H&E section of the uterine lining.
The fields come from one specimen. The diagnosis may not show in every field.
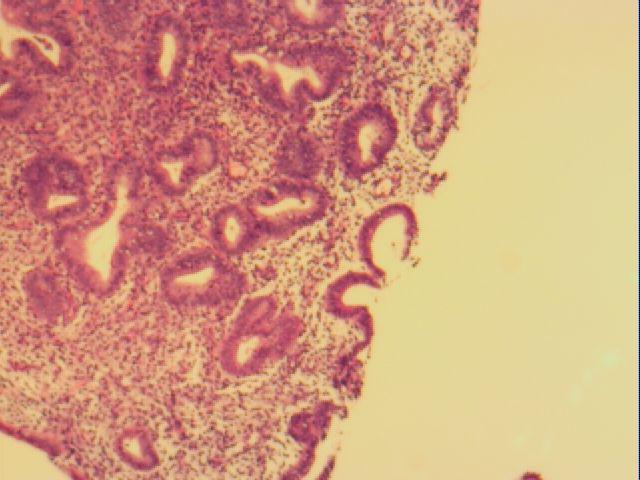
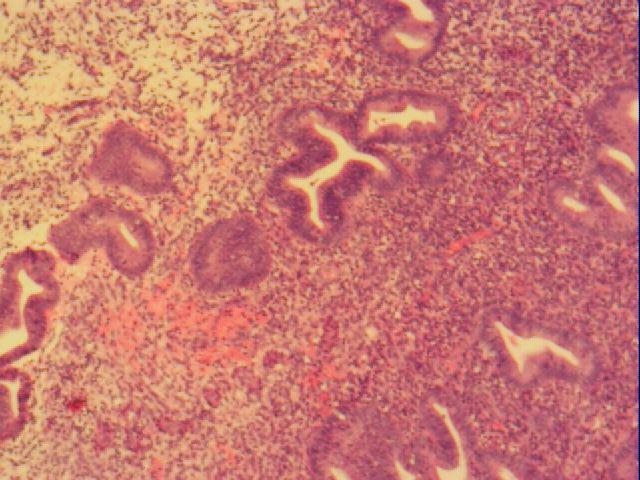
The findings are those of an endometrial polyp.